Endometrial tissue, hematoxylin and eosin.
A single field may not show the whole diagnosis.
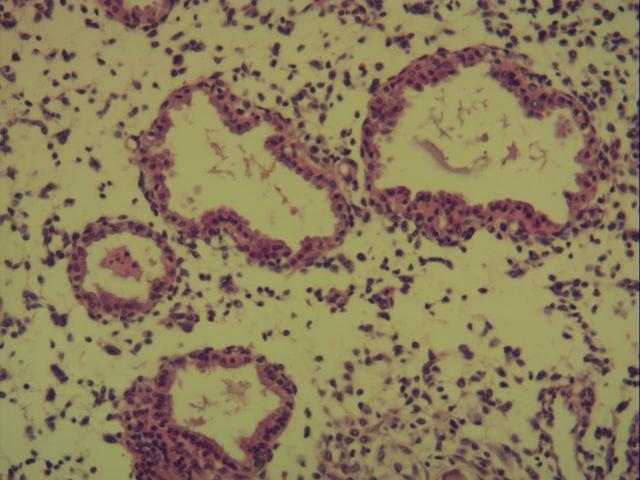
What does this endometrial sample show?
Secretory-phase endometrium.